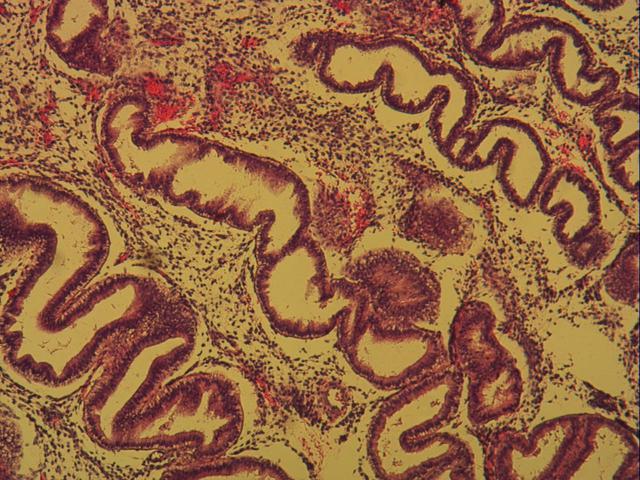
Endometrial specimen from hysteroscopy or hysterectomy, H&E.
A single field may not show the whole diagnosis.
Diagnosis: normal endometrium, secretory (luteal) phase.